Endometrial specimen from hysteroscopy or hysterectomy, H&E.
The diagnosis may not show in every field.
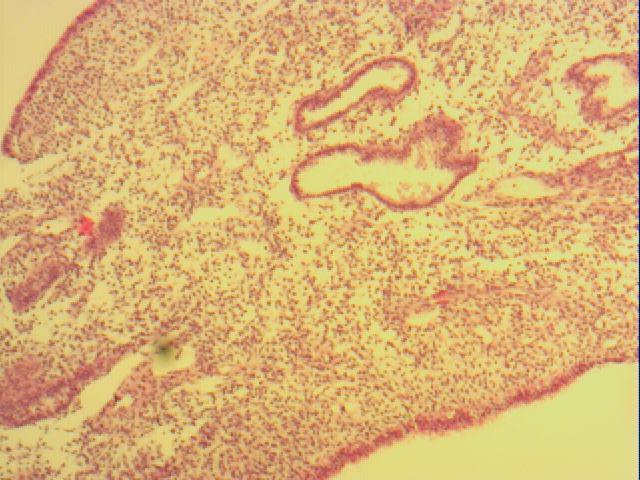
Impression: endometrial polyp.